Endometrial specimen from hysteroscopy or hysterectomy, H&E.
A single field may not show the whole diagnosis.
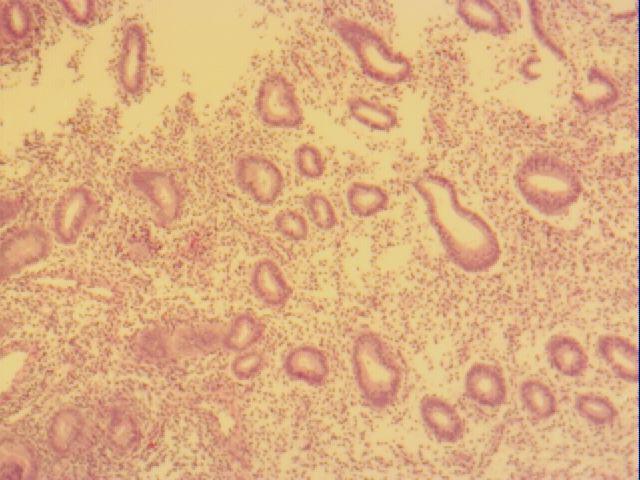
Appearances are of normal proliferative endometrium.